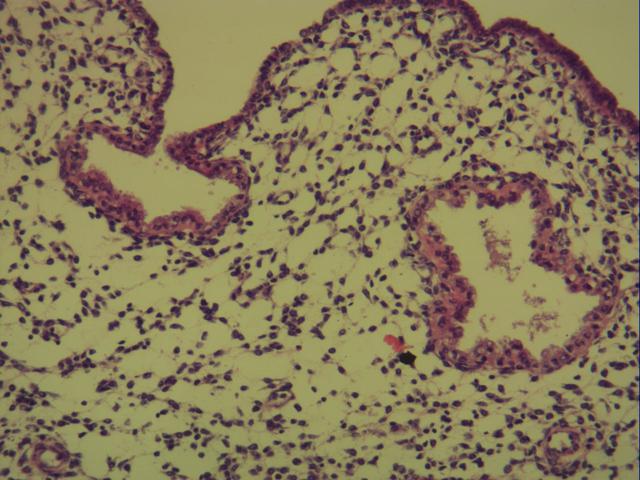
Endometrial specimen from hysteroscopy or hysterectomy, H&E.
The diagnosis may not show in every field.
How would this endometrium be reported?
Normal secretory endometrium.